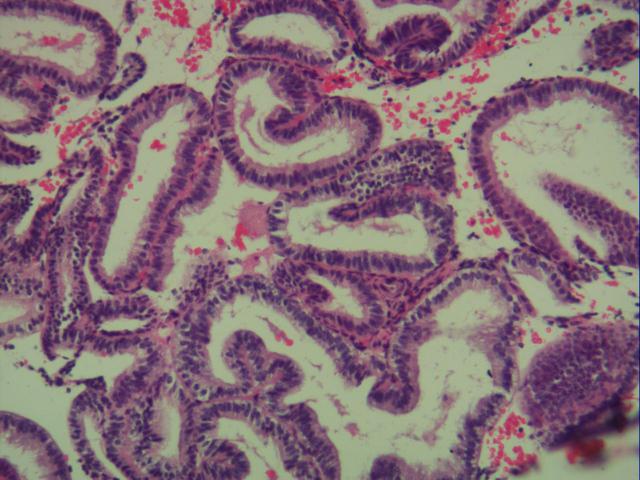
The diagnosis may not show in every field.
H&E section of the uterine lining.
The findings are those of normal secretory endometrium.